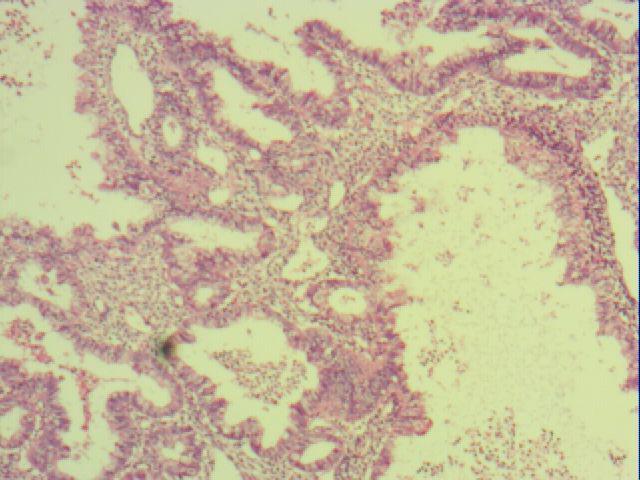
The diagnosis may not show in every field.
Endometrium, H&E.
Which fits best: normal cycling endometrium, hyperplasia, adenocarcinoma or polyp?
Hyperplasia.
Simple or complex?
Complex.